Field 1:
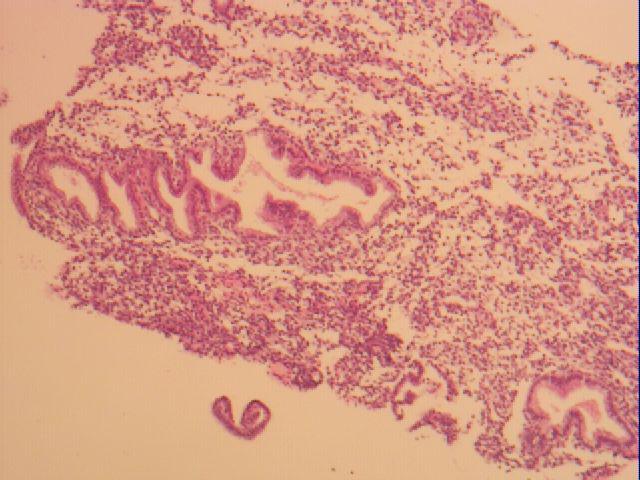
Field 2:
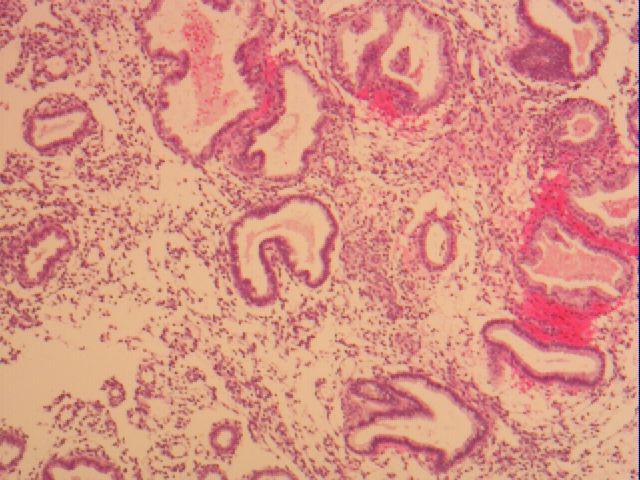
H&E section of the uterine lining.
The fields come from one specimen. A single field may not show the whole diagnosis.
Impression: secretory-phase endometrium.